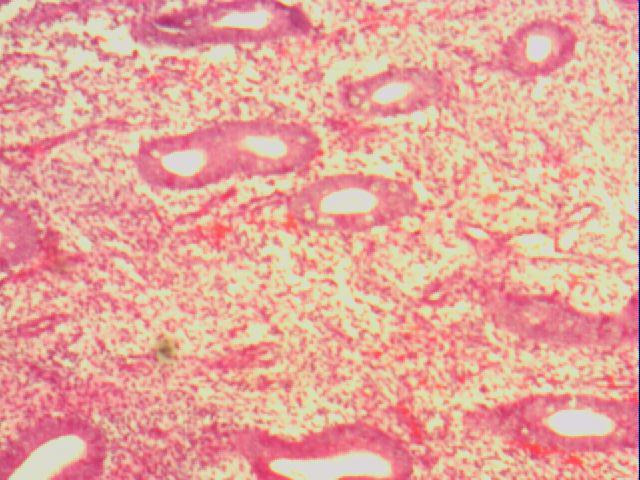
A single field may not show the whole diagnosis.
Endometrial specimen from hysteroscopy or hysterectomy, H&E.
Diagnosis: endometrial polyp.